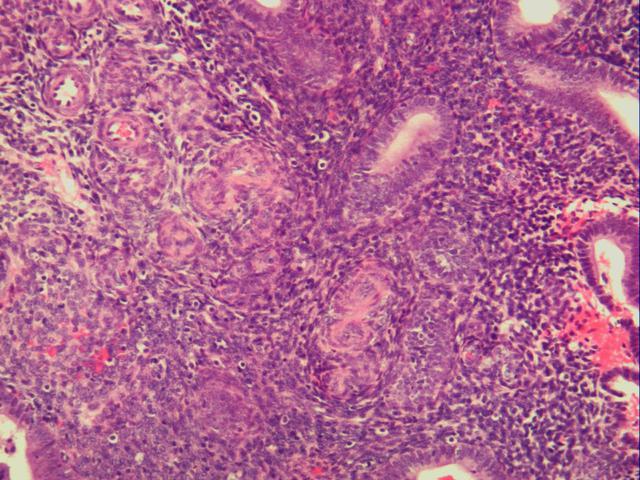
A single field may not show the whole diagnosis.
Endometrial tissue, hematoxylin and eosin.
The tissue shows an endometrial polyp.